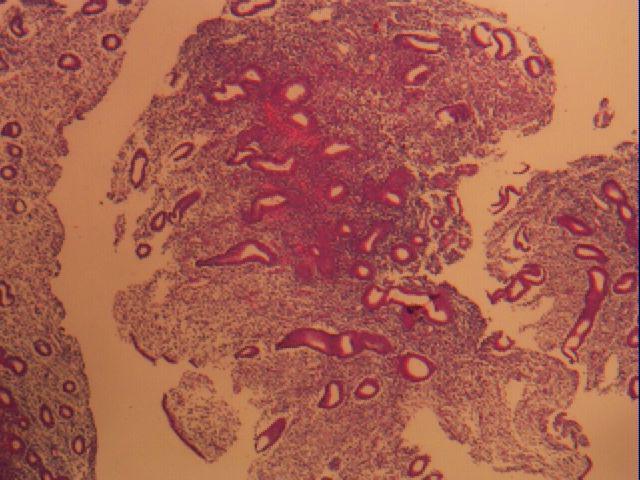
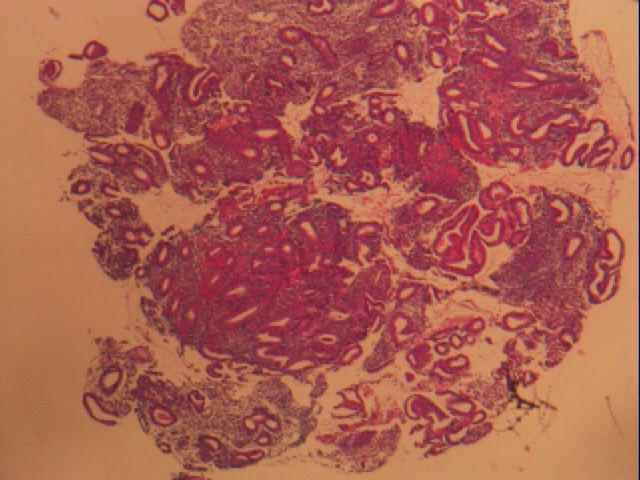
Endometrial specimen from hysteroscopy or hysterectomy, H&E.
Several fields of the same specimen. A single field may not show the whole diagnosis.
Diagnosis: benign endometrial polyp.